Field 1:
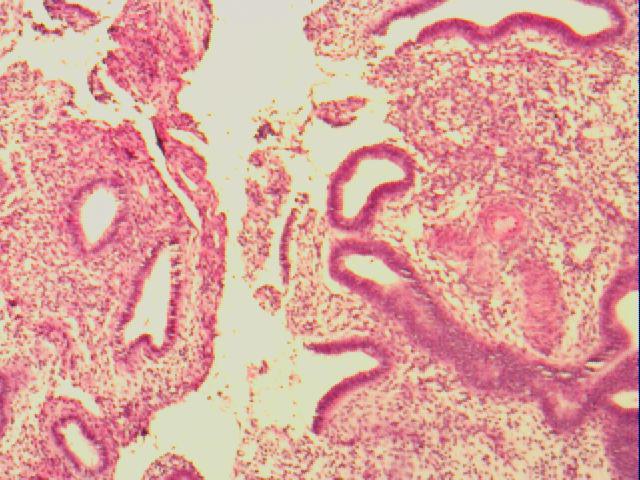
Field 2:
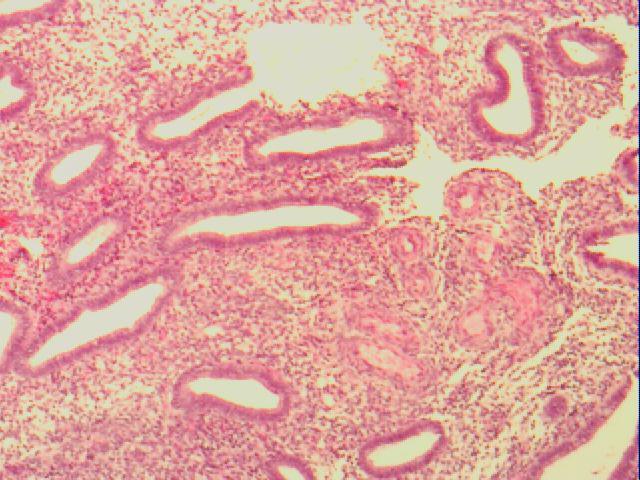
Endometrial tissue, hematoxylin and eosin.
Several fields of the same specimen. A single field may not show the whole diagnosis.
The tissue shows a benign endometrial polyp.